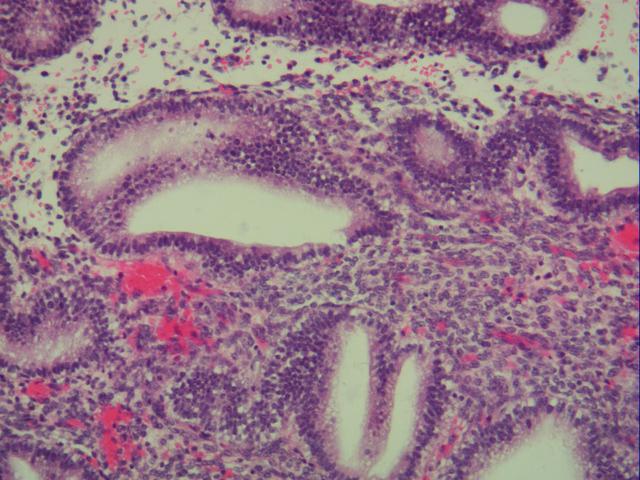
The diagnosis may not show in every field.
Endometrium, H&E.
Diagnosis: normal endometrium, secretory (luteal) phase.